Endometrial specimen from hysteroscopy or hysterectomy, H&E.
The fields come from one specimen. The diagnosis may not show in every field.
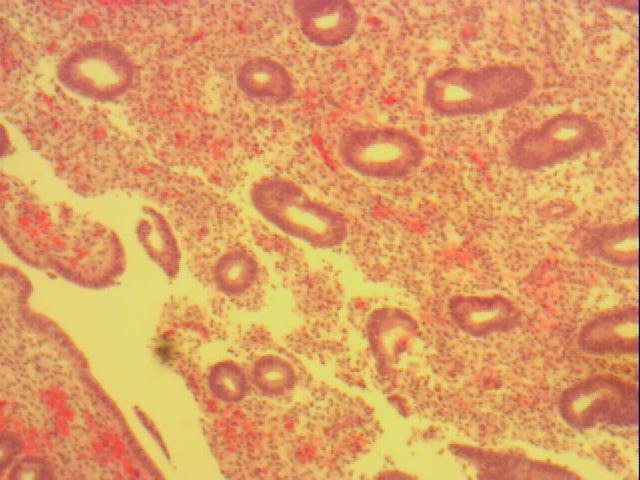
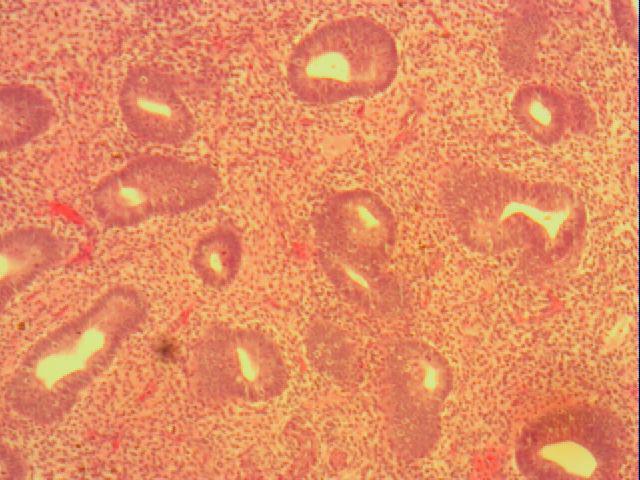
Diagnosis: benign endometrial polyp.